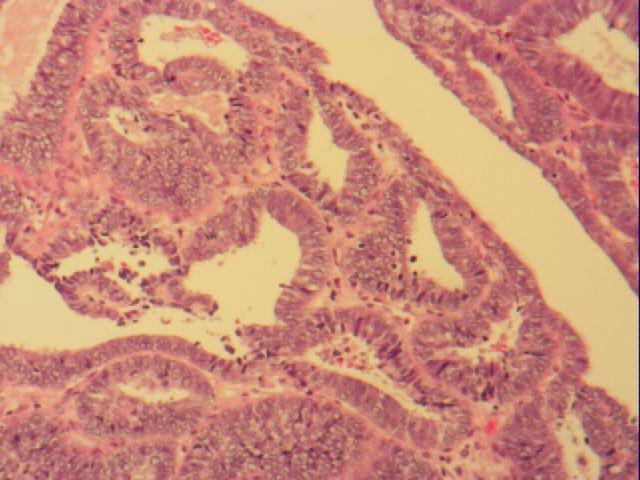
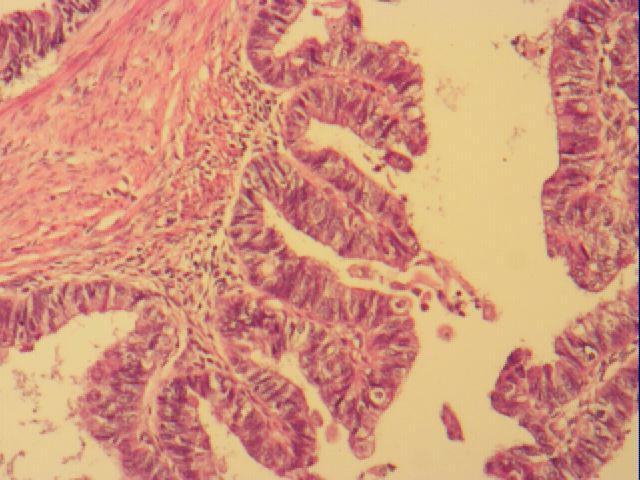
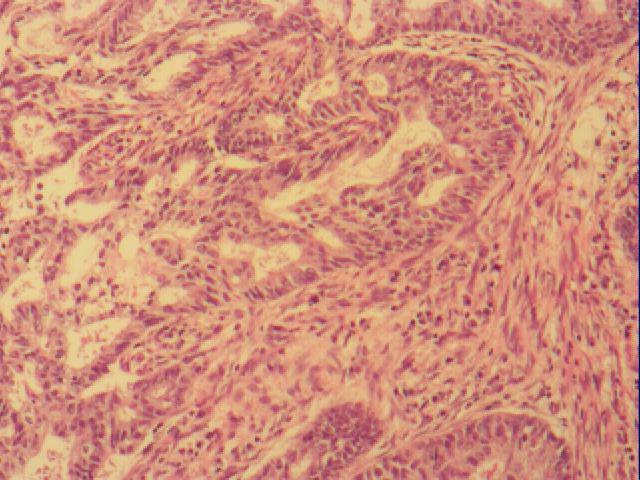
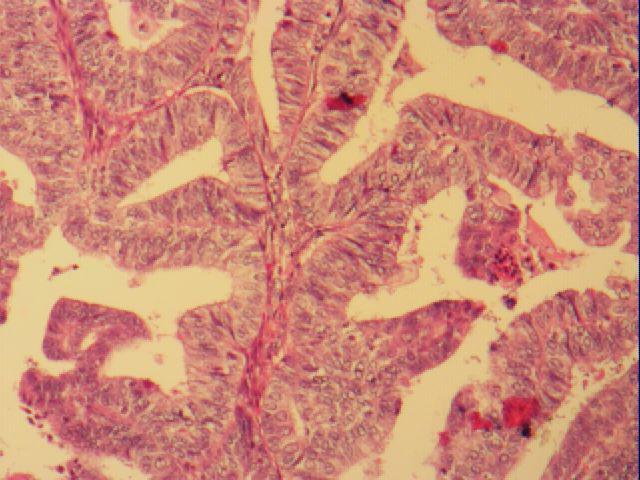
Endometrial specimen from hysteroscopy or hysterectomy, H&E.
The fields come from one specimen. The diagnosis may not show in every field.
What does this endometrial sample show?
Adenocarcinoma of the endometrium.